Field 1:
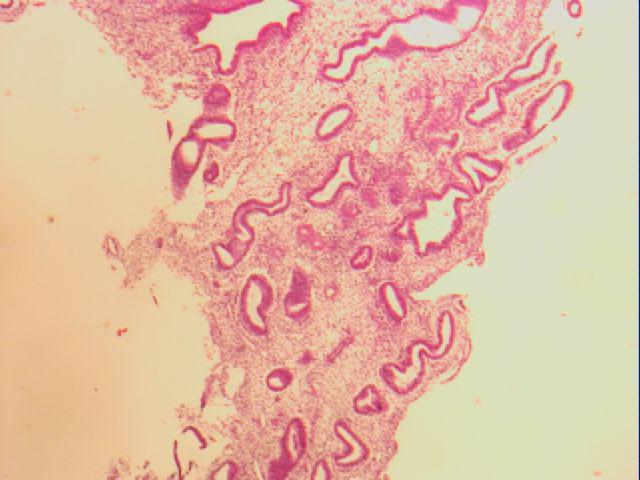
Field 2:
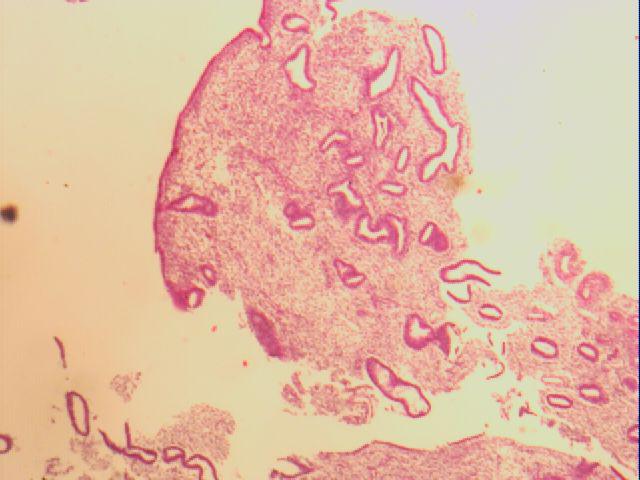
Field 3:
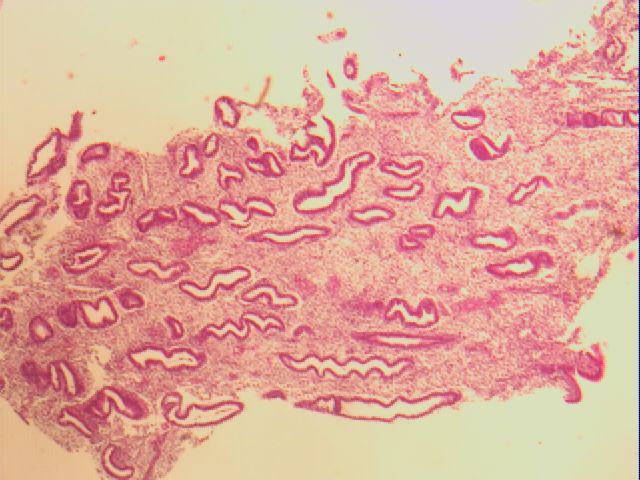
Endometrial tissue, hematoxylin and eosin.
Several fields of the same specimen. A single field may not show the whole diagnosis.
Diagnosis: normal endometrium, proliferative (follicular) phase.